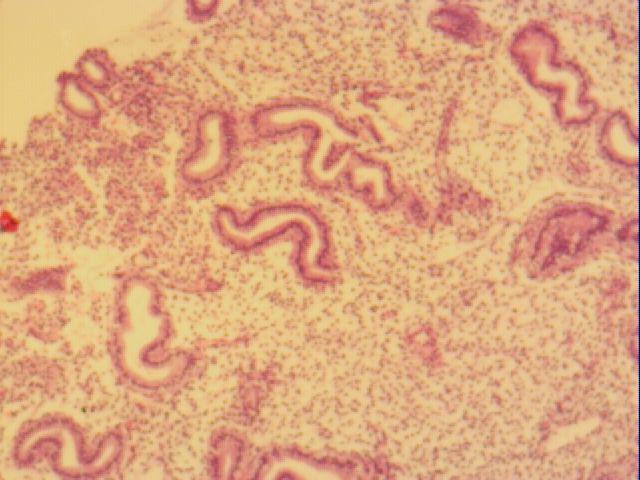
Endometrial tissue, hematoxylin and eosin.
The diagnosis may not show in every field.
The findings are those of normal endometrium, secretory (luteal) phase.